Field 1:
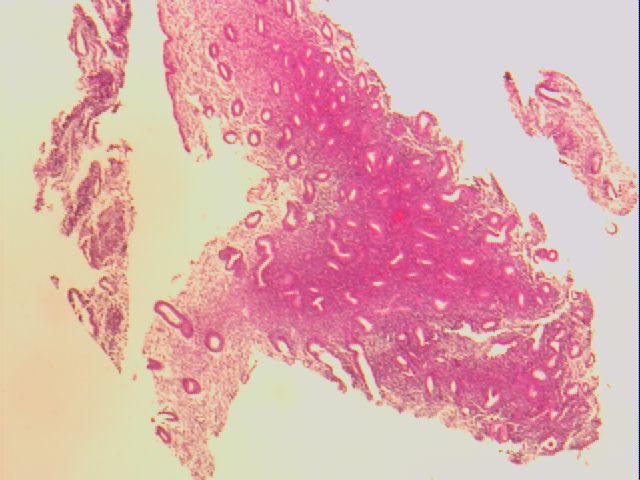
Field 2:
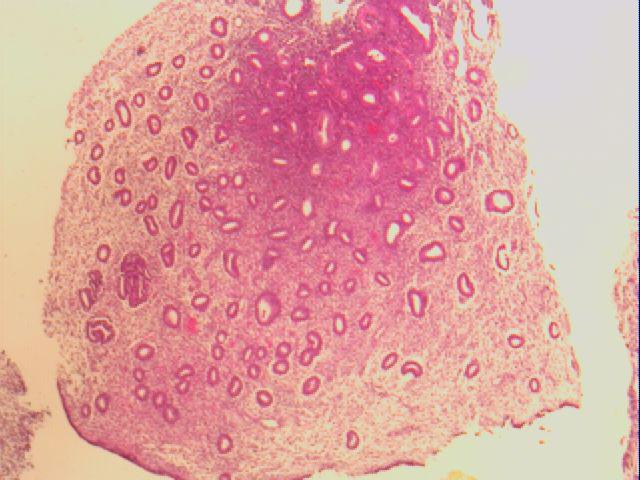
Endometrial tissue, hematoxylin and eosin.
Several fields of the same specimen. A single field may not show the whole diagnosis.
Impression: endometrial polyp.